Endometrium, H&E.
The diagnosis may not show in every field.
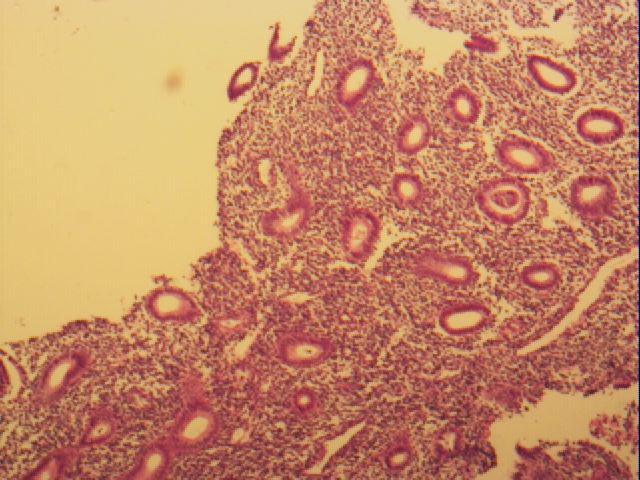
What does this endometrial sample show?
Normal proliferative endometrium.